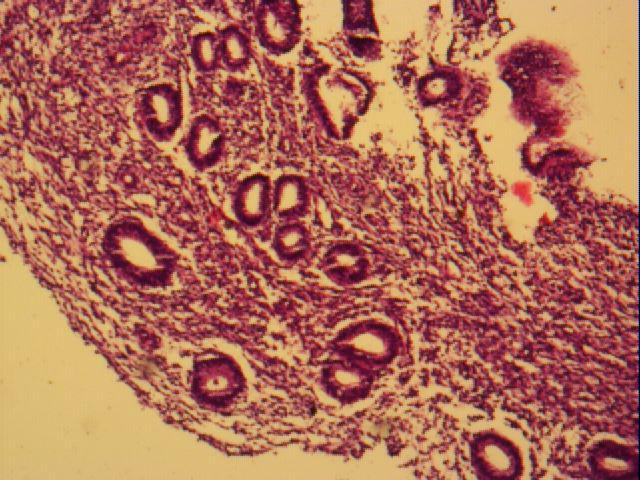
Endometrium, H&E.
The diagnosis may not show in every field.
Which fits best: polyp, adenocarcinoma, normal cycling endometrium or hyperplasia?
Normal cycling endometrium.
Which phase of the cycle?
Proliferative.